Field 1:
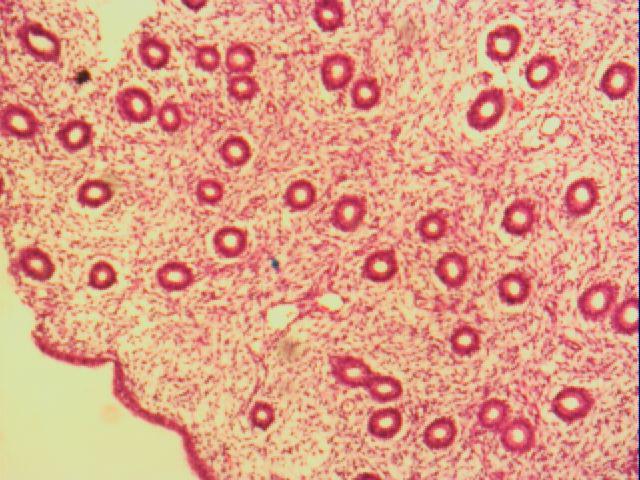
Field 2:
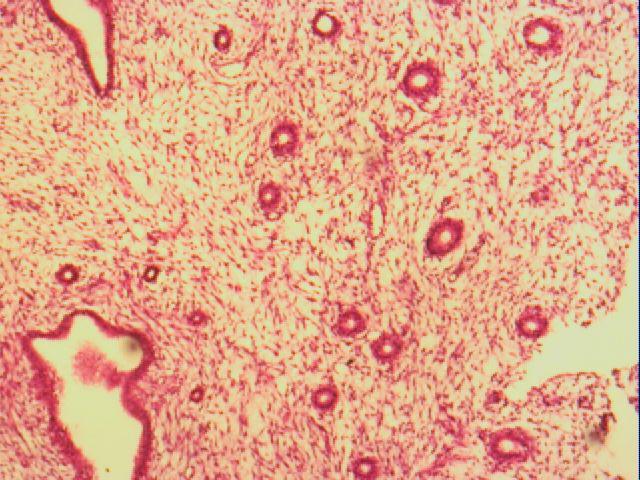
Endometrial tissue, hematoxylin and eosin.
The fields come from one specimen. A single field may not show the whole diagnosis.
Impression: normal proliferative endometrium.